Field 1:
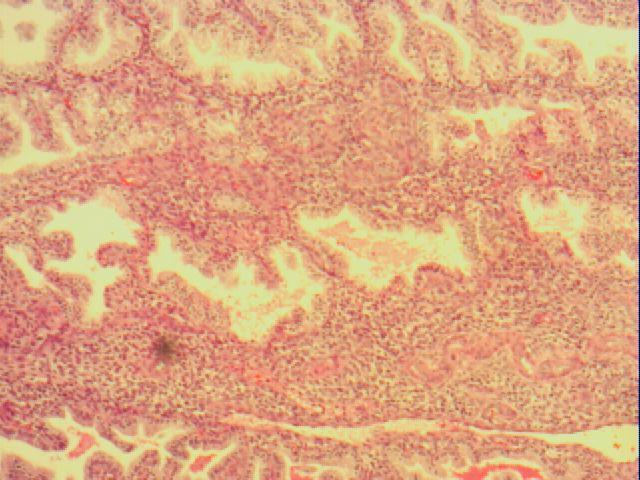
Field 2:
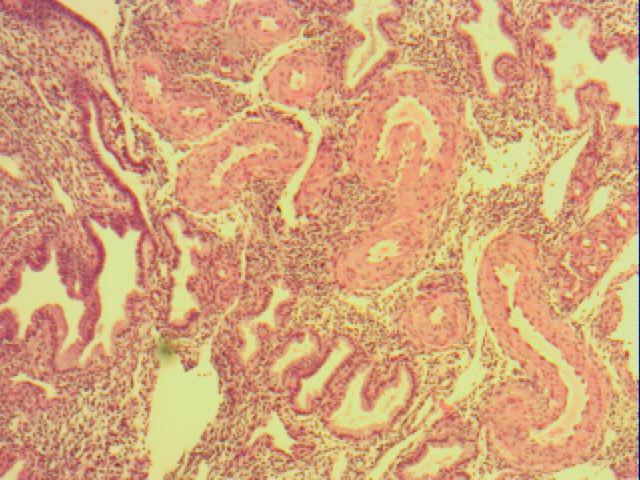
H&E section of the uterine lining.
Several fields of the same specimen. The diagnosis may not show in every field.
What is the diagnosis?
Normal secretory endometrium.